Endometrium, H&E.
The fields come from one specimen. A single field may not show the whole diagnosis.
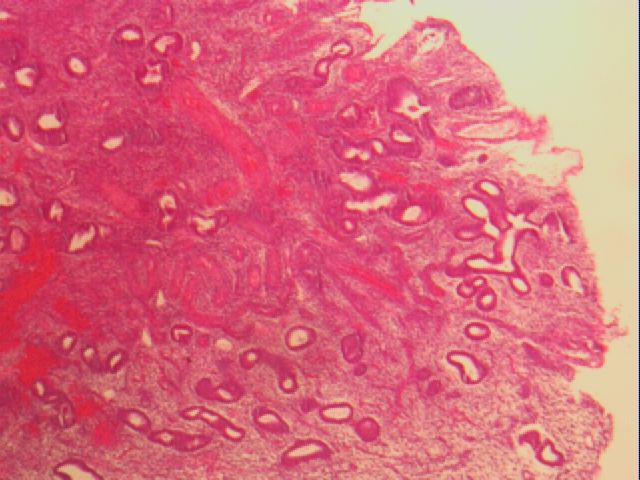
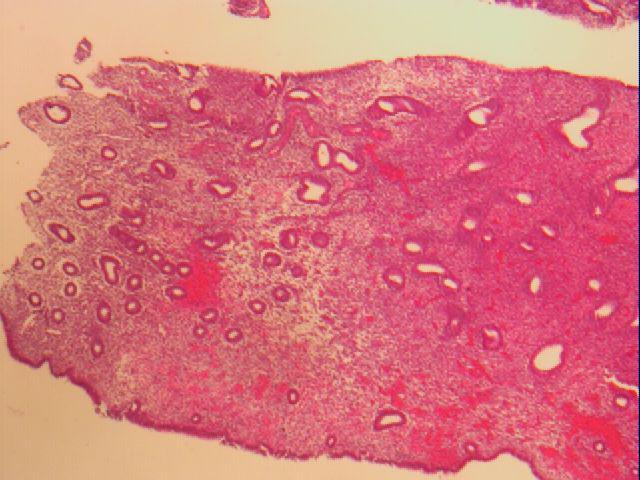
Diagnosis: benign endometrial polyp.